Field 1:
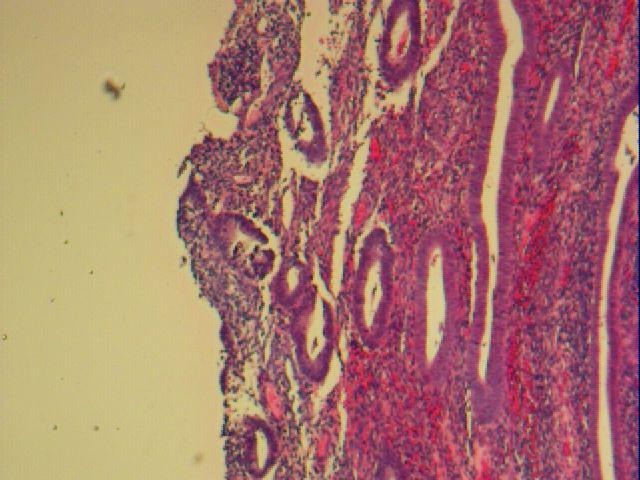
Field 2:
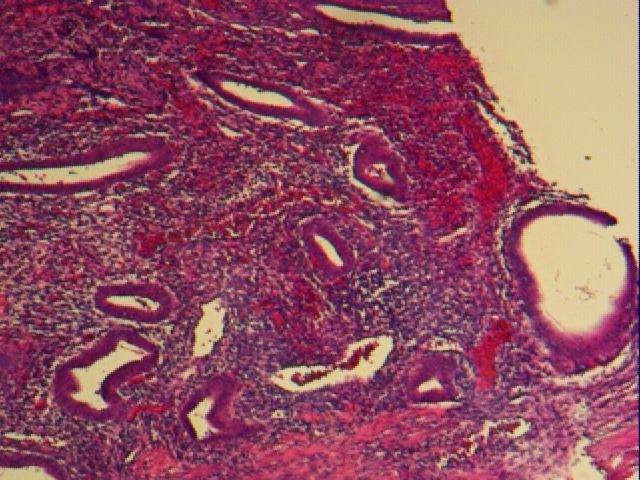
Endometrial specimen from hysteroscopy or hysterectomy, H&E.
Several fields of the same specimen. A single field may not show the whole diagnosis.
Diagnosis: normal proliferative endometrium.